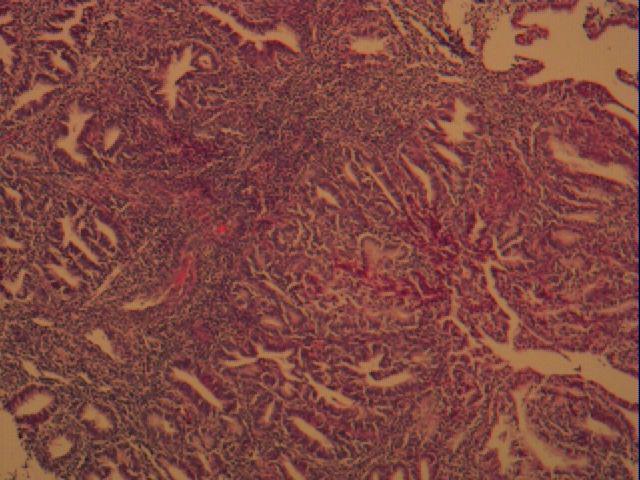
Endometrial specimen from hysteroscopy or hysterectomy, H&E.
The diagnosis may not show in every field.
Impression: endometrial hyperplasia, complex pattern.